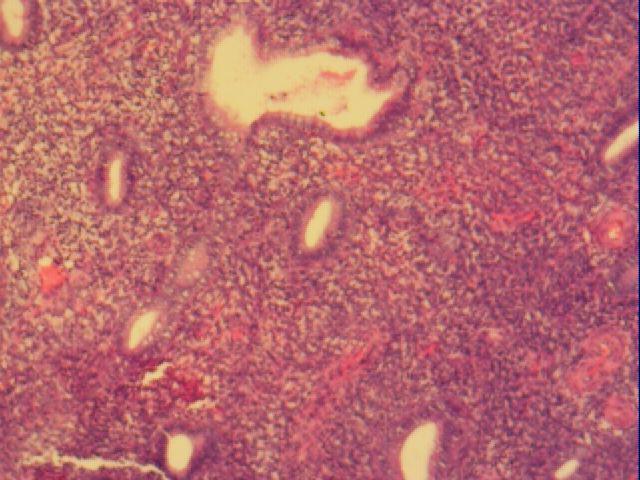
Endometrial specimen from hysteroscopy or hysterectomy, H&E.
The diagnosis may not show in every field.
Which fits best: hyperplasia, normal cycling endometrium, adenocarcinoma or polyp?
Polyp.